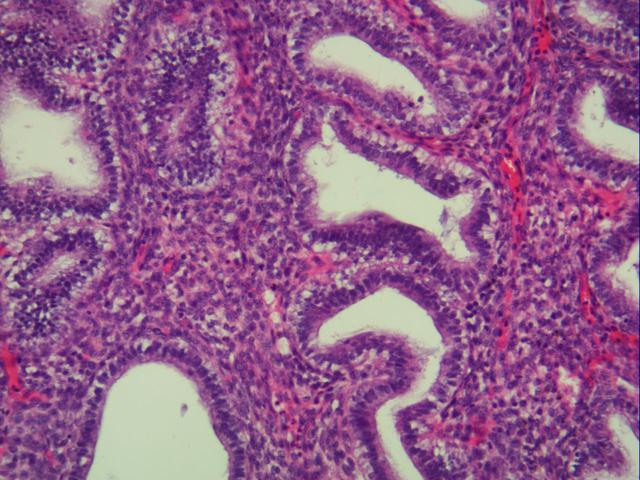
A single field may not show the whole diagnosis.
Endometrial specimen from hysteroscopy or hysterectomy, H&E.
Impression: secretory-phase endometrium.